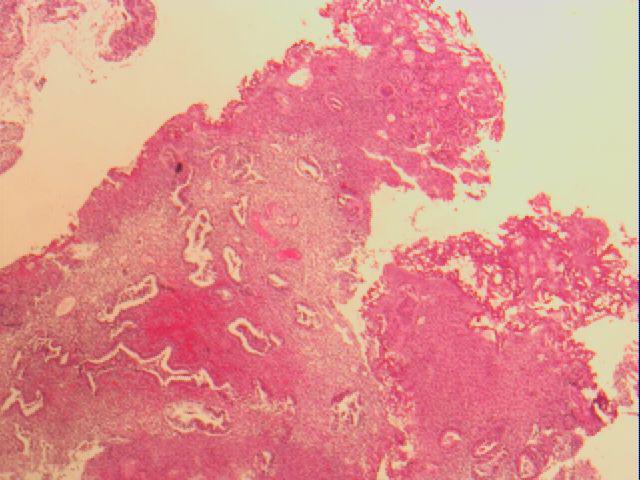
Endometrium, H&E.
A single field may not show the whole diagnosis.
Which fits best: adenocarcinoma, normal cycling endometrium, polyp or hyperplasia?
Polyp.